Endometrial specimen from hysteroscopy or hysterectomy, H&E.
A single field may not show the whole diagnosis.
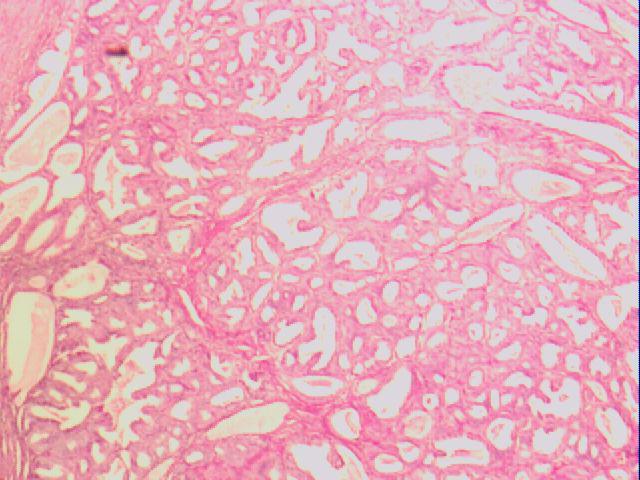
Diagnosis: adenocarcinoma of the endometrium.